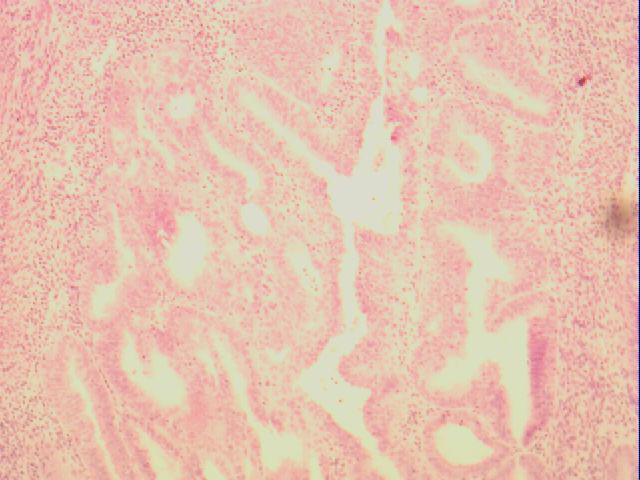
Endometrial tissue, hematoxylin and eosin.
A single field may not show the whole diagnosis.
Impression: complex endometrial hyperplasia.